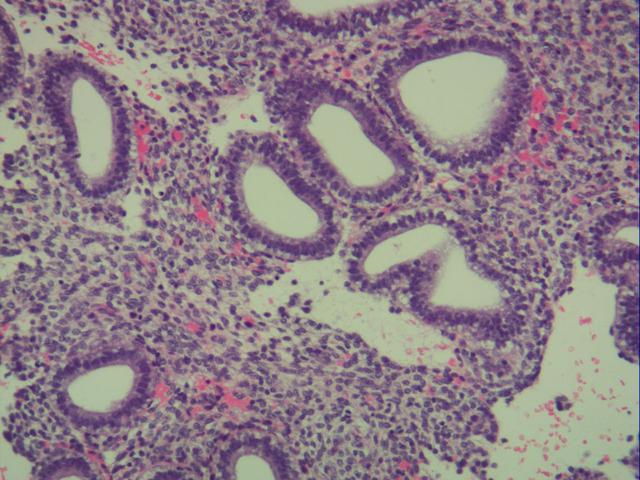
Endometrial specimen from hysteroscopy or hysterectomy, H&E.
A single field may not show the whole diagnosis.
Diagnosis: secretory-phase endometrium.